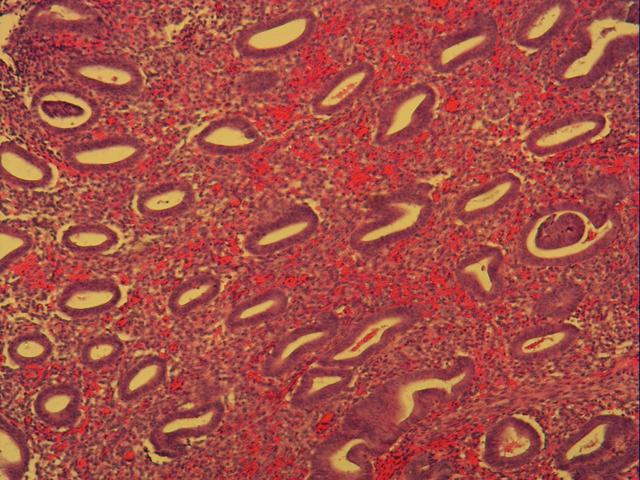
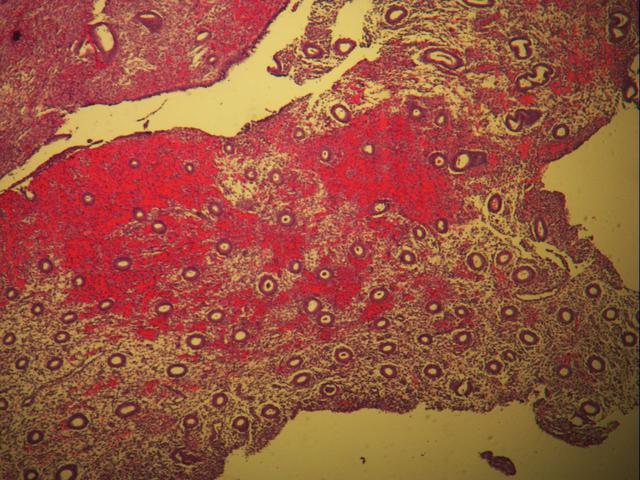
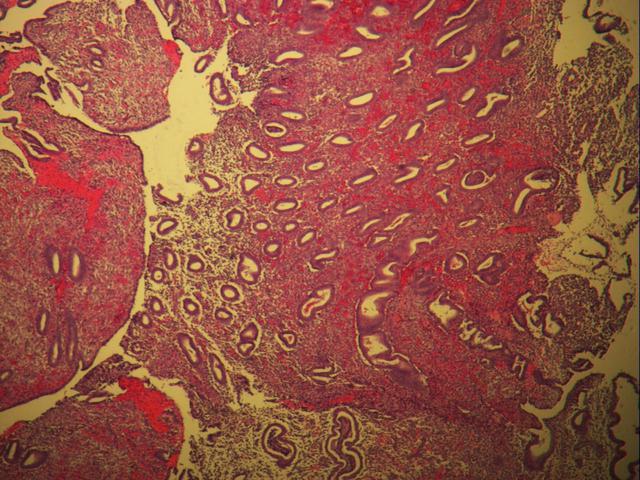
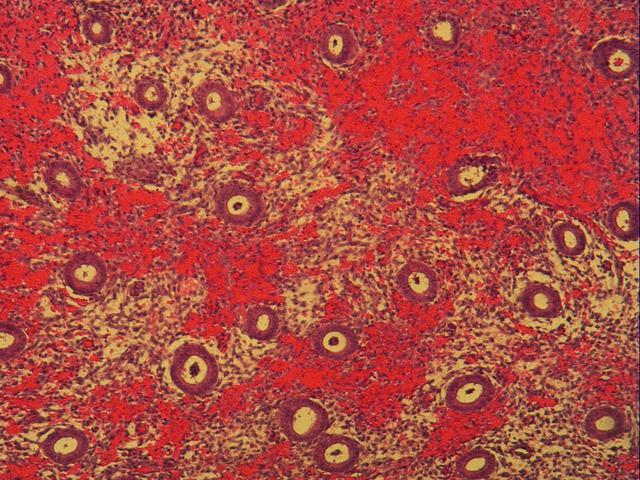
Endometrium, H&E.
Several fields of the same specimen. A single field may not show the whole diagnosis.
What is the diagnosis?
Normal proliferative endometrium.